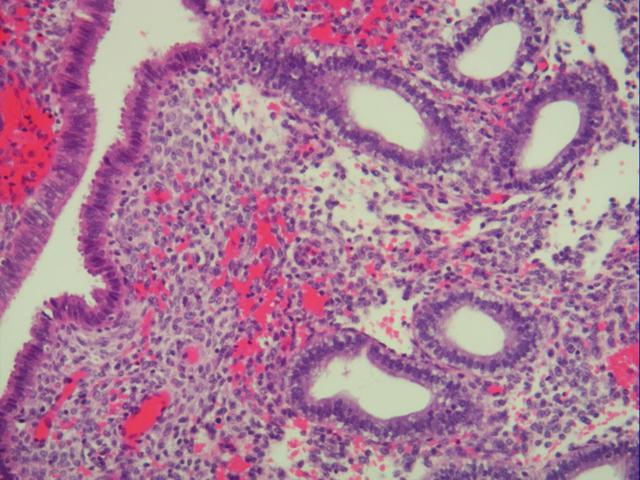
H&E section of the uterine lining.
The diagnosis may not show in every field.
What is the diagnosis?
Normal secretory endometrium.